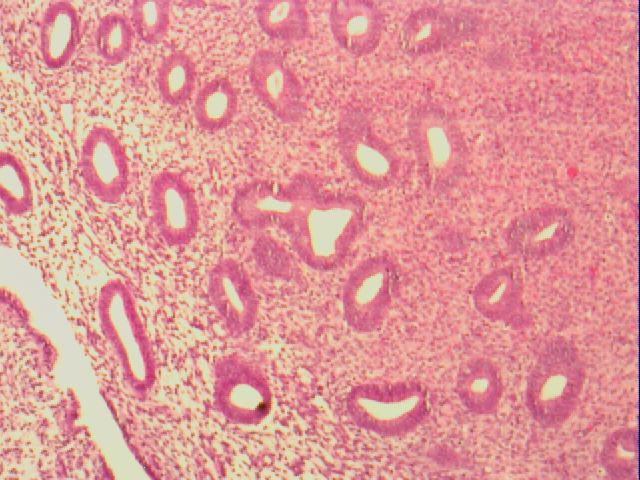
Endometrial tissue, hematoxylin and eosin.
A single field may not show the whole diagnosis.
Impression: normal proliferative endometrium.